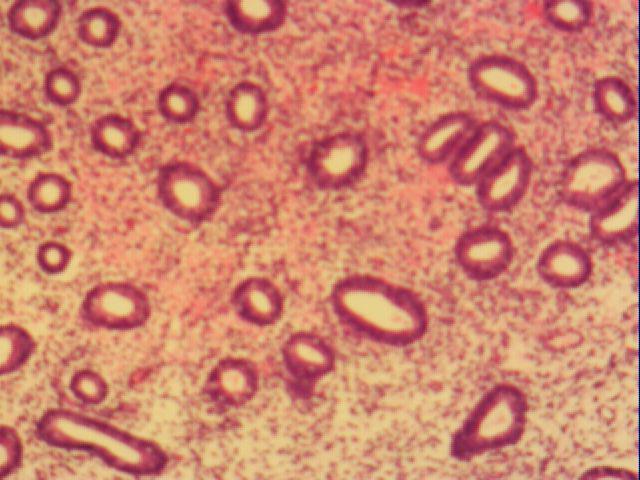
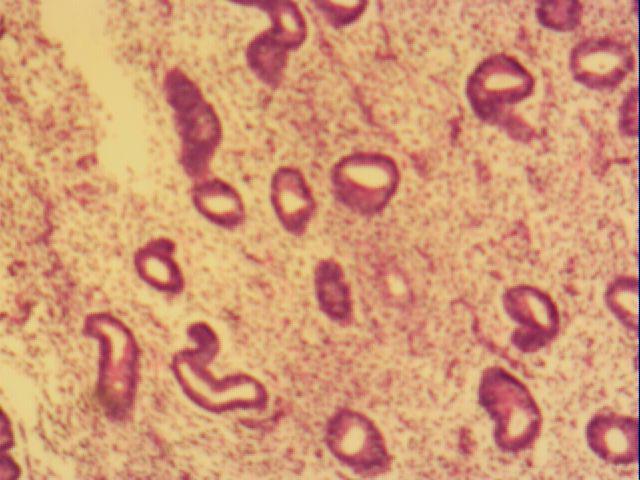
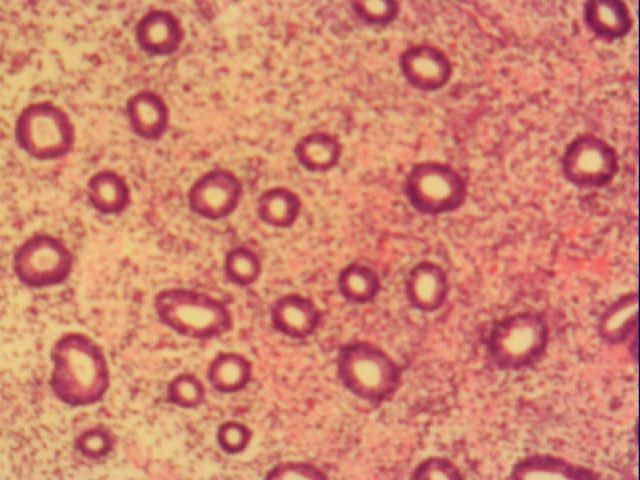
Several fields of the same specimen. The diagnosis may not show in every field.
Endometrial tissue, hematoxylin and eosin.
Diagnosis: proliferative-phase endometrium.